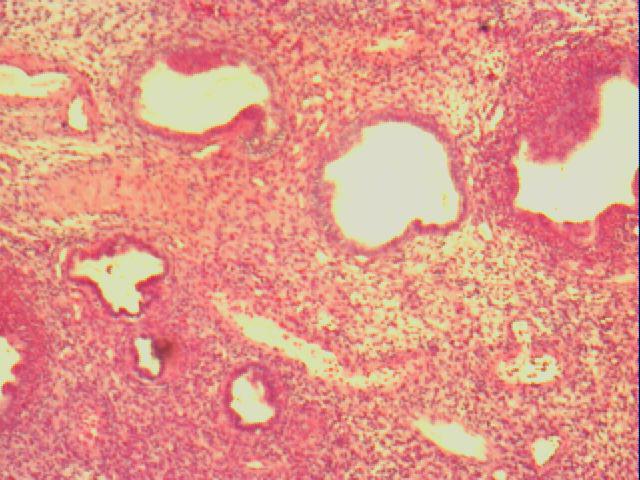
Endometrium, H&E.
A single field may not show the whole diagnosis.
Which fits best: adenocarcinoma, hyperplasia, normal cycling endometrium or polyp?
Normal cycling endometrium.
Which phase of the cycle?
Secretory.